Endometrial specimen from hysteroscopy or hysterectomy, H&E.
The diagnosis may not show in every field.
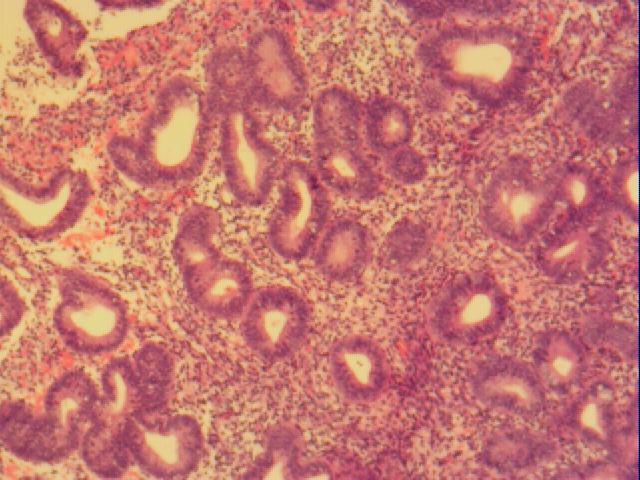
Diagnosis: benign endometrial polyp.